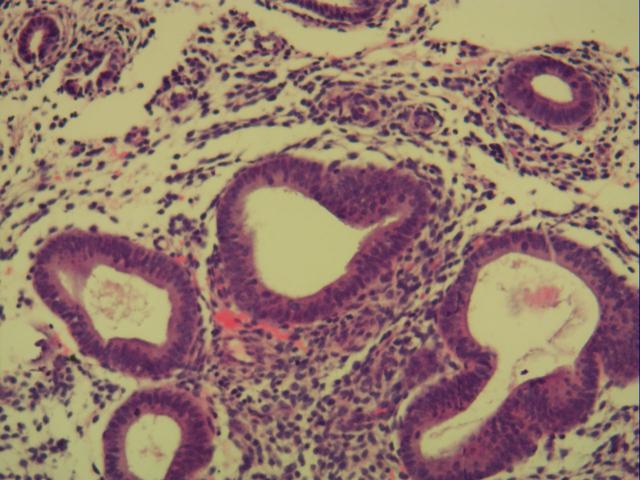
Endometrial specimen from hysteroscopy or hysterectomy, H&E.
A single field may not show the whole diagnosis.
Appearances are of normal proliferative endometrium.